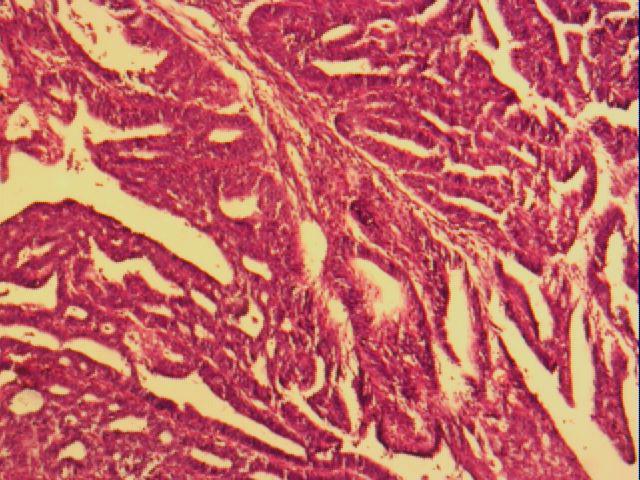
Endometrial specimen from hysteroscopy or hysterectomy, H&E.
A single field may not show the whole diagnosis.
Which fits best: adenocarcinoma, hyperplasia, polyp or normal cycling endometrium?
Adenocarcinoma.